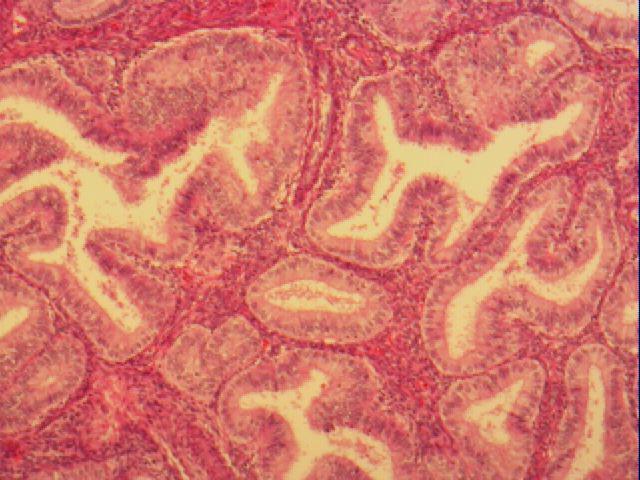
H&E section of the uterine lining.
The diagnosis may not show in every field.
Diagnosis: normal endometrium, secretory (luteal) phase.